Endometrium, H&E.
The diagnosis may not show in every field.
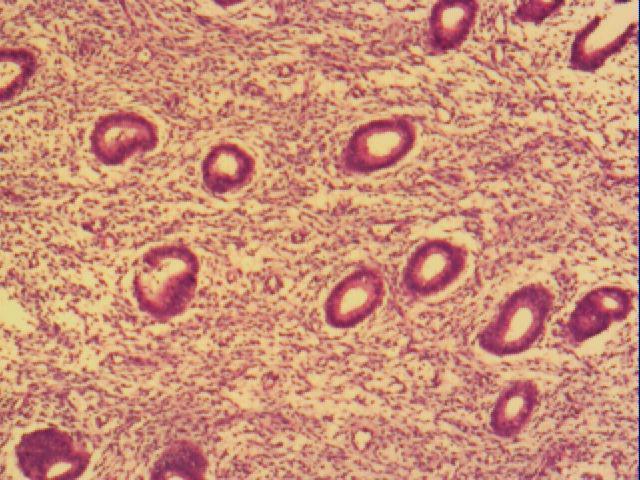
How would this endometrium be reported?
Proliferative-phase endometrium.